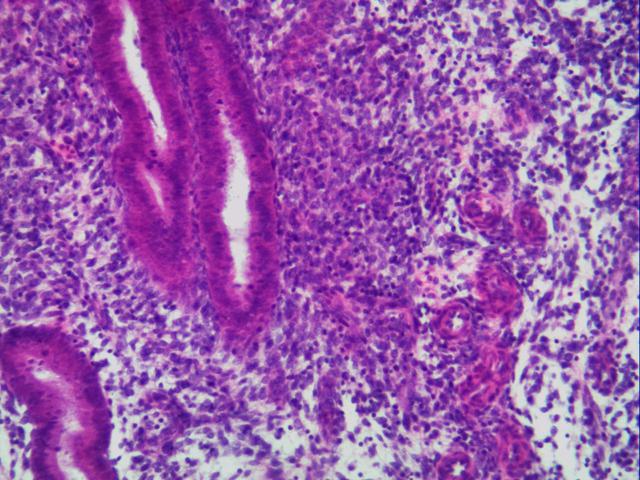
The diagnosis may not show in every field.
Endometrium, H&E.
Diagnosis: benign endometrial polyp.